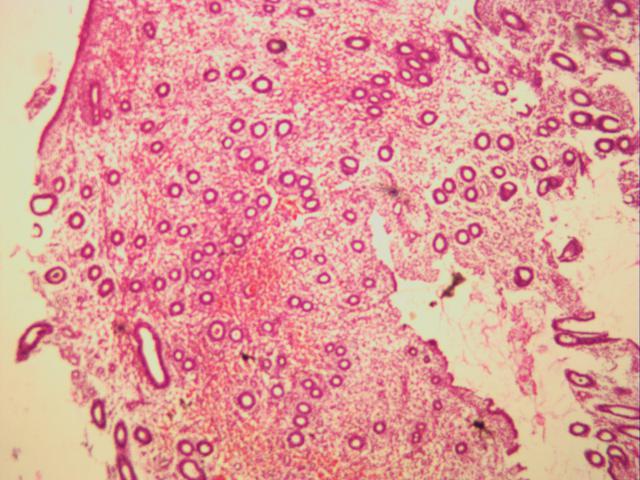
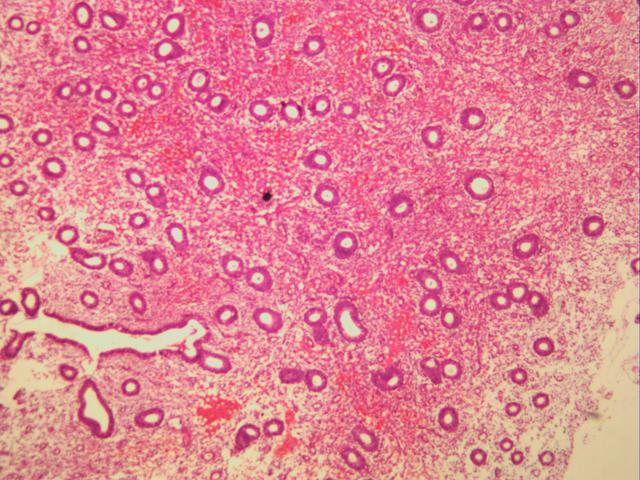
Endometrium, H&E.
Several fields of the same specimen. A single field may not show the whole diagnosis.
Appearances are of normal proliferative endometrium.